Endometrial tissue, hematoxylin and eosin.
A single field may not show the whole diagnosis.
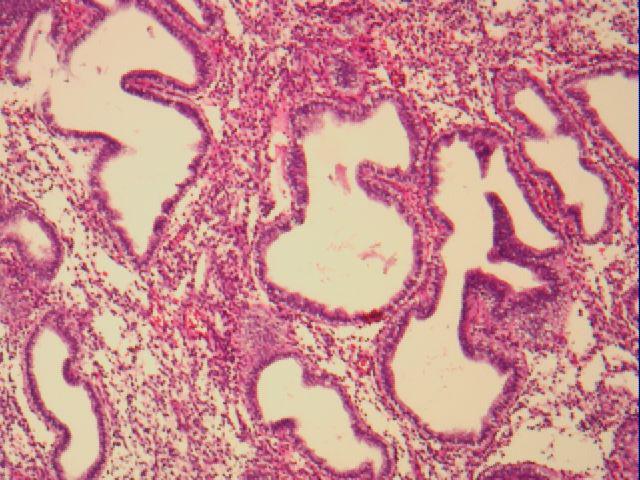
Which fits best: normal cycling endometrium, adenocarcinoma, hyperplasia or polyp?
Normal cycling endometrium.
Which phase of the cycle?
Secretory.